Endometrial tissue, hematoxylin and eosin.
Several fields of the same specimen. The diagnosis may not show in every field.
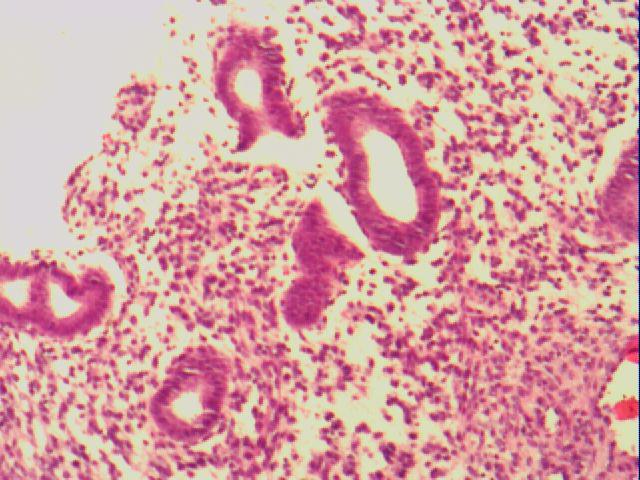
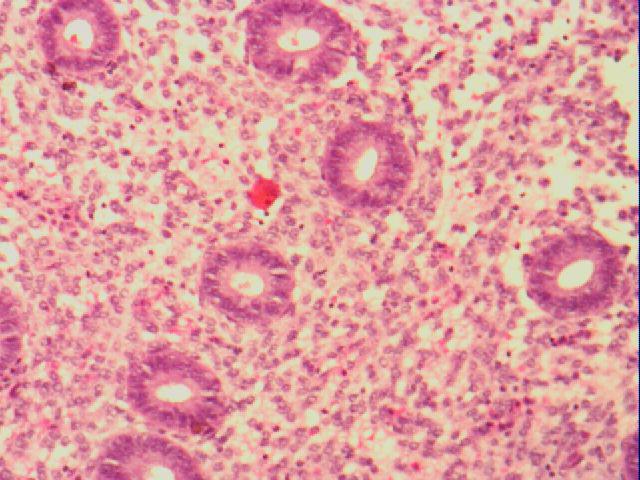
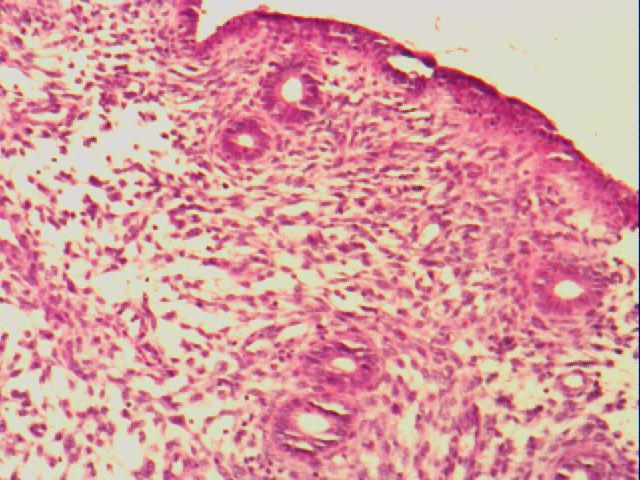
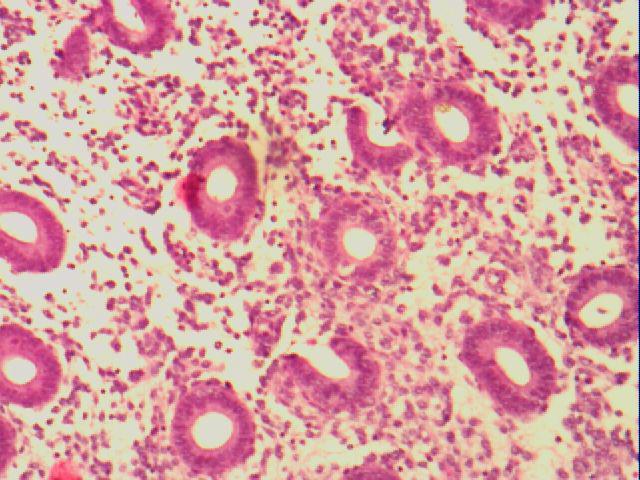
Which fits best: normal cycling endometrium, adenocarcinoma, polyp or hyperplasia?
Normal cycling endometrium.
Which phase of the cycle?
Proliferative.